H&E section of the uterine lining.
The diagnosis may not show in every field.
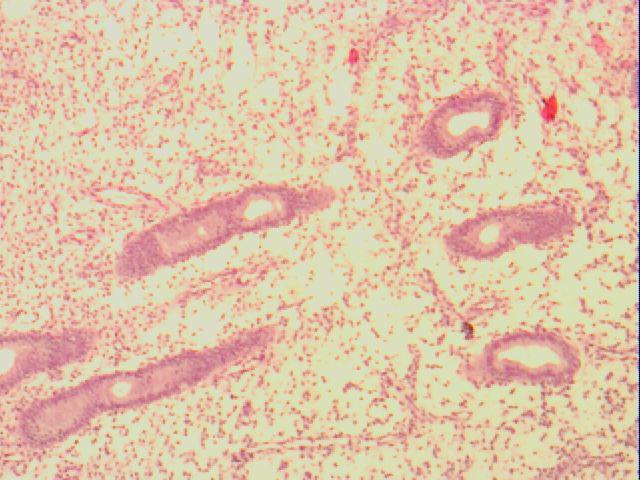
Diagnosis: proliferative-phase endometrium.